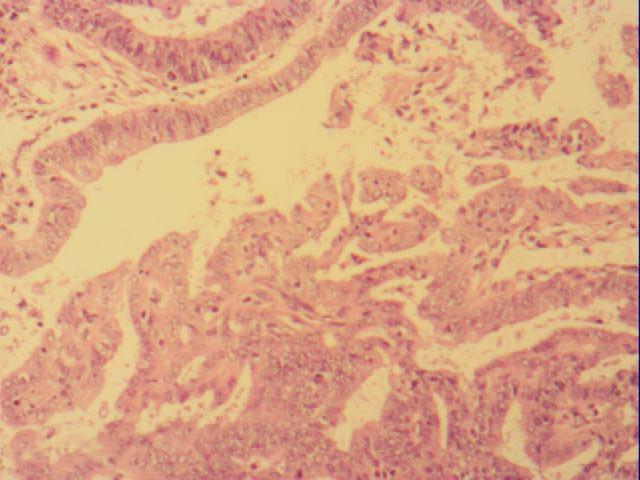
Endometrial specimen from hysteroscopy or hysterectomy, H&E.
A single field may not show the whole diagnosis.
Diagnosis: endometrial adenocarcinoma.